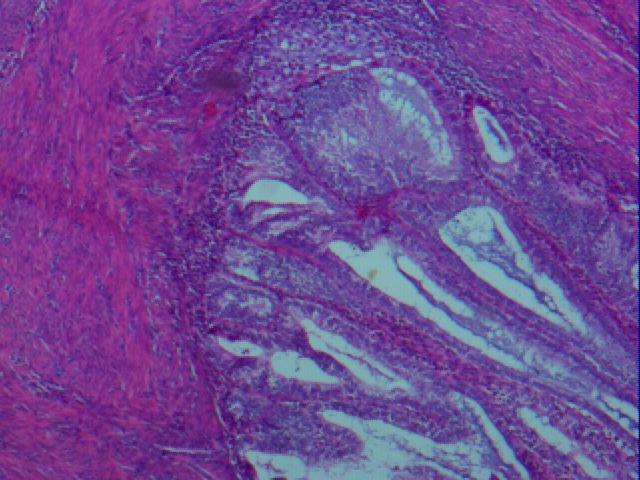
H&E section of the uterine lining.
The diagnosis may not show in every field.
Diagnosis: endometrial adenocarcinoma.